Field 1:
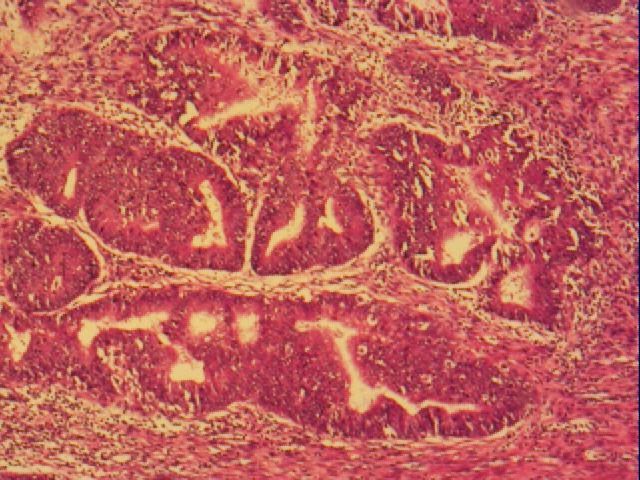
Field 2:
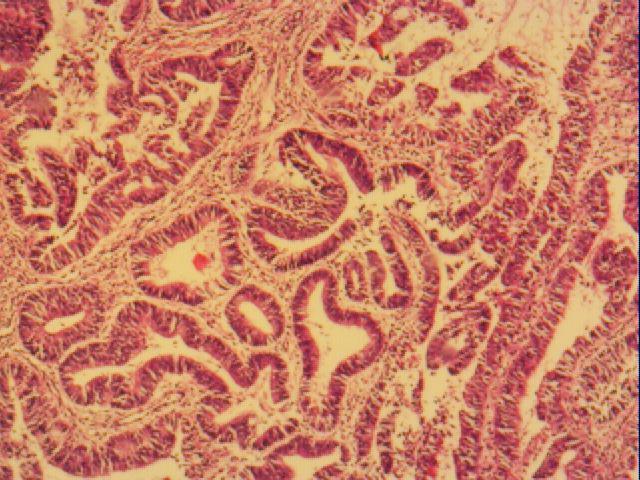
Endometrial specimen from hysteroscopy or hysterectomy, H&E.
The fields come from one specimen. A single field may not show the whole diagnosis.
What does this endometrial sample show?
Adenocarcinoma of the endometrium.